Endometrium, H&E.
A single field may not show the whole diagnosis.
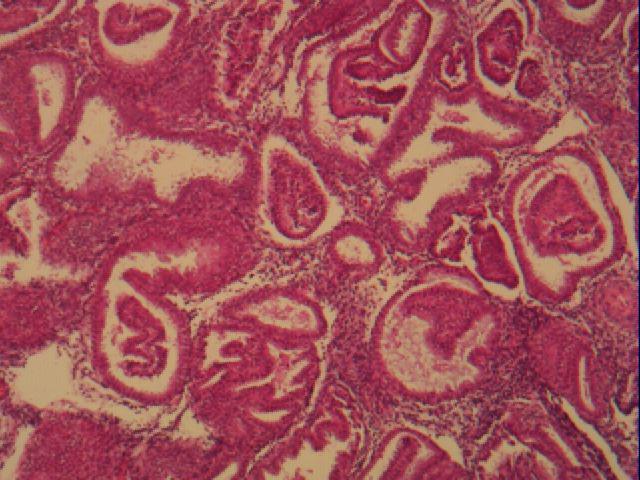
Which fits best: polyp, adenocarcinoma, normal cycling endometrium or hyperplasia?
Normal cycling endometrium.
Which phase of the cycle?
Secretory.